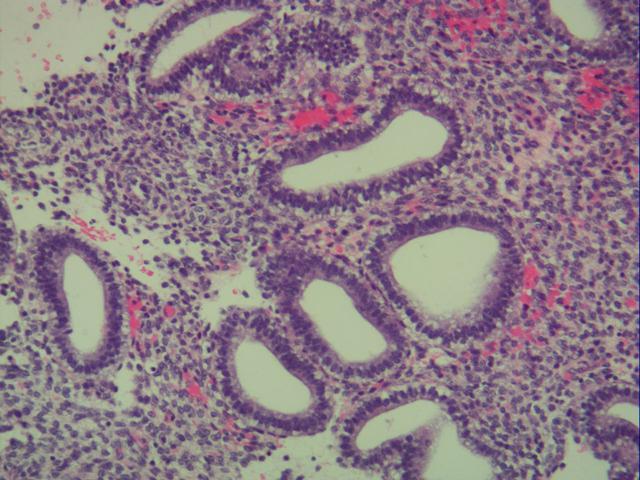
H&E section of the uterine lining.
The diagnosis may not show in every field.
Diagnosis: normal secretory endometrium.